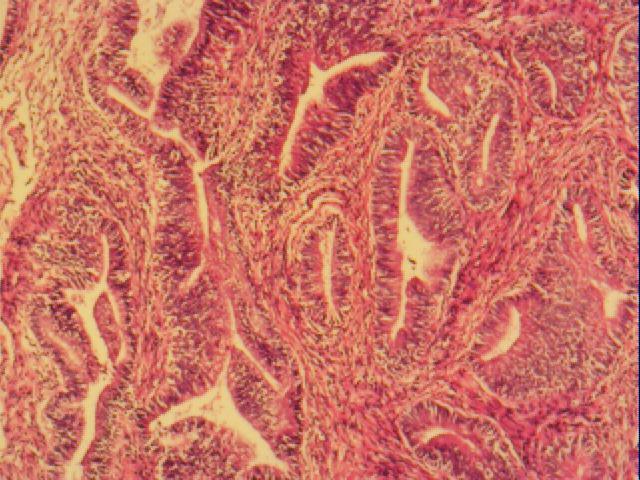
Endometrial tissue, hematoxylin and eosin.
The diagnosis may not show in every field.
Impression: endometrial adenocarcinoma.